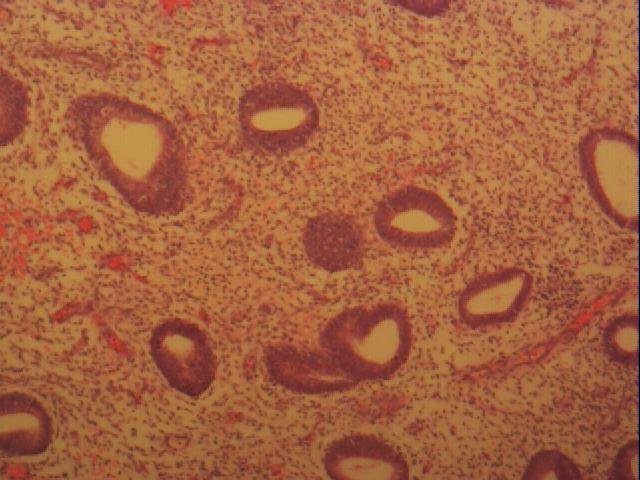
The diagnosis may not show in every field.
Endometrial tissue, hematoxylin and eosin.
Impression: normal proliferative endometrium.